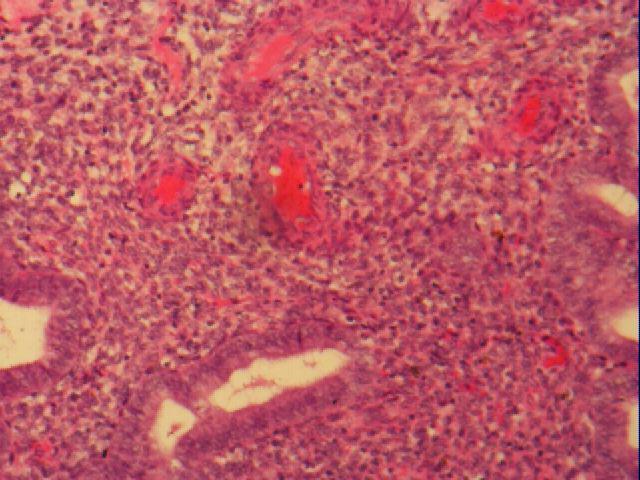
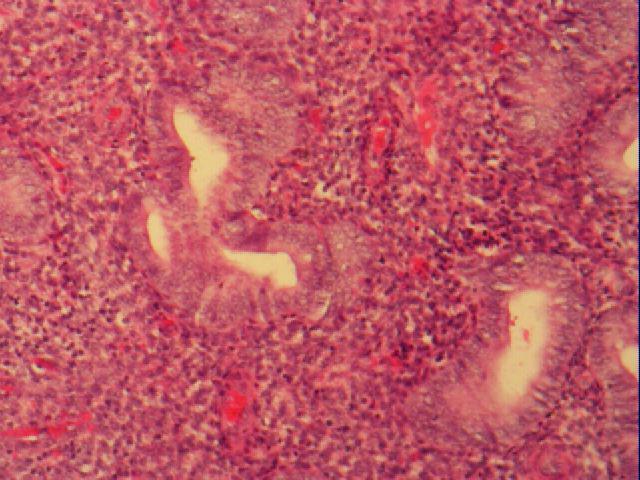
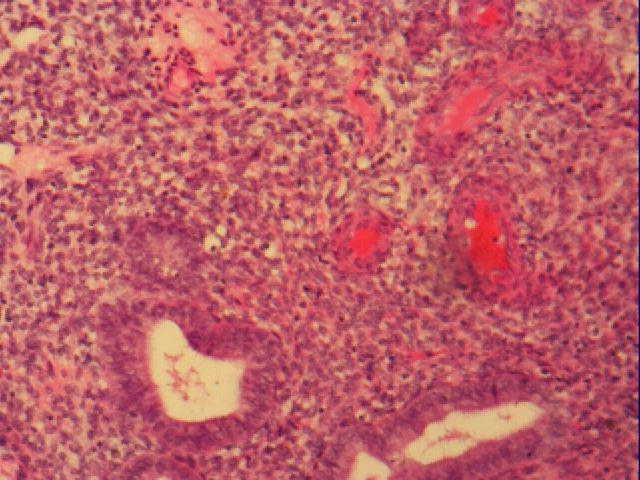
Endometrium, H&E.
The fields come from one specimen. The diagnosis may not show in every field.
The findings are those of a benign endometrial polyp.